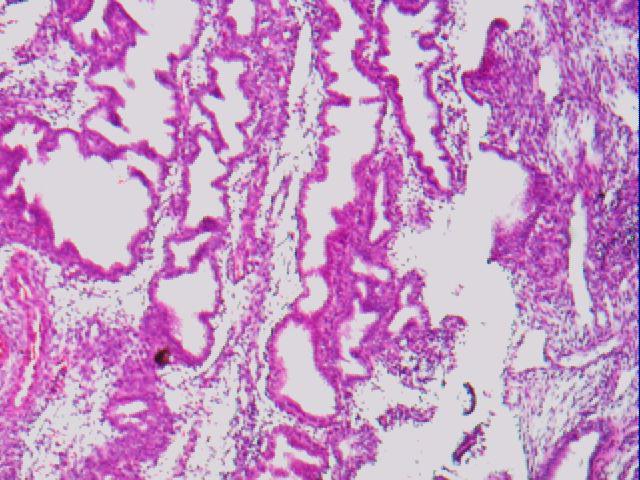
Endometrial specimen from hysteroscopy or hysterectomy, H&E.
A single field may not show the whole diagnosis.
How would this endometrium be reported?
Secretory-phase endometrium.